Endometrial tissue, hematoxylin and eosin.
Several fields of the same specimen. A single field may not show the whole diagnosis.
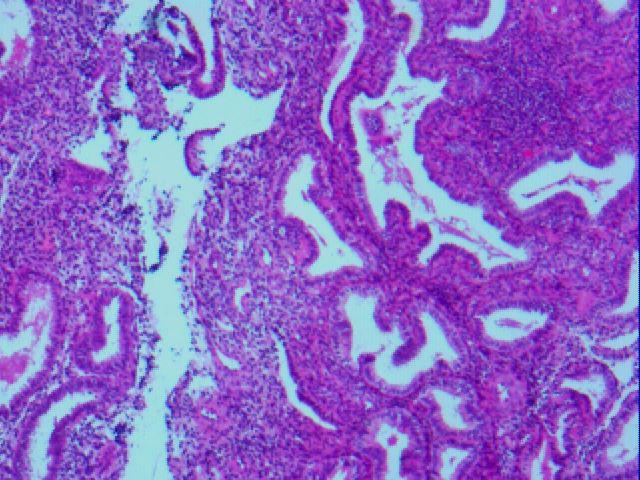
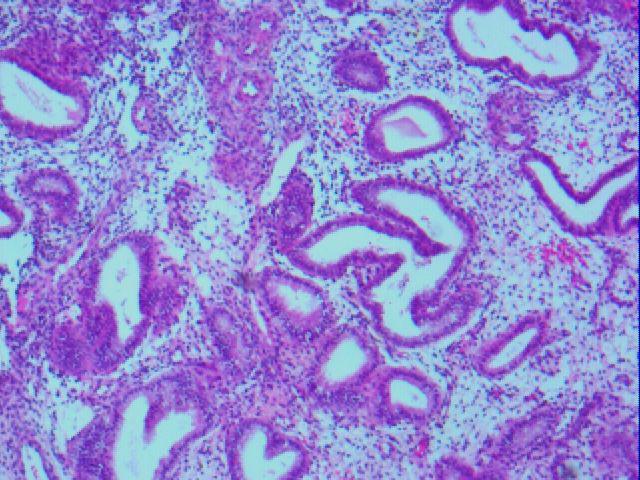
Diagnosis: endometrial polyp.